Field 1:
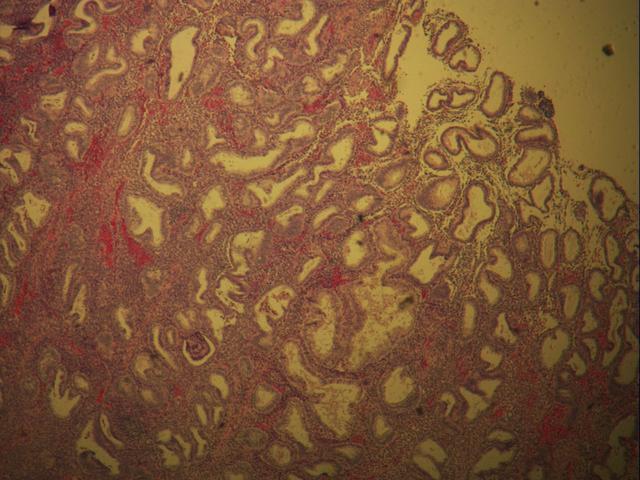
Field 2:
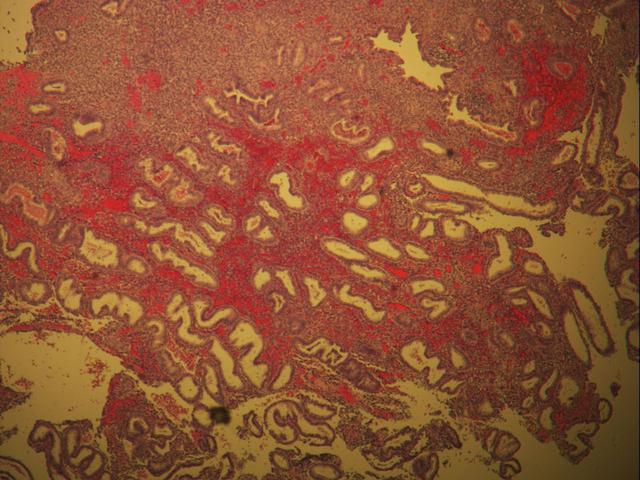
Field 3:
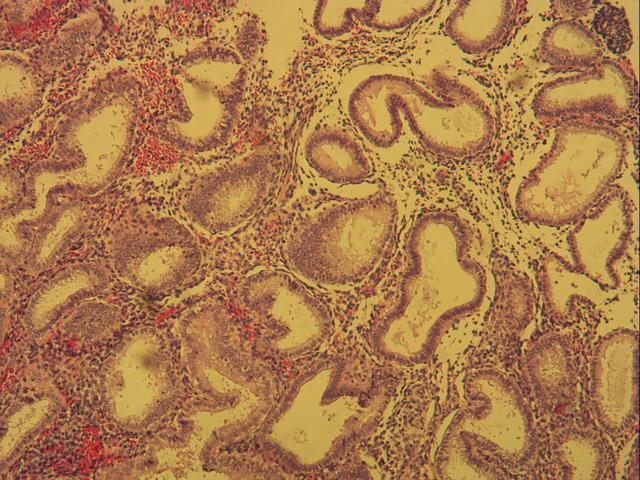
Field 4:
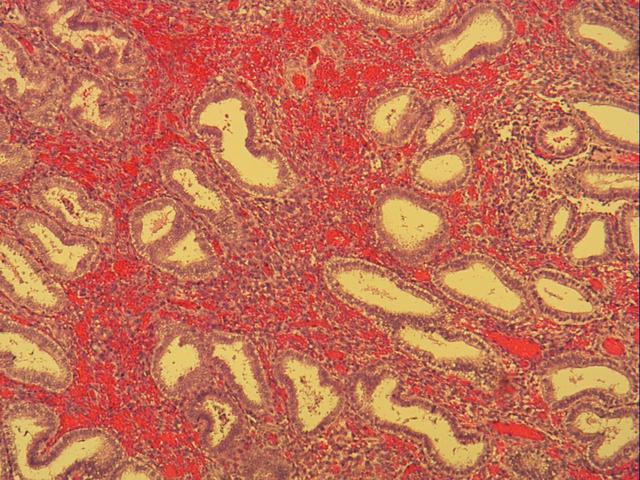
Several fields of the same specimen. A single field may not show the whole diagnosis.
H&E section of the uterine lining.
The tissue shows normal endometrium, secretory (luteal) phase.